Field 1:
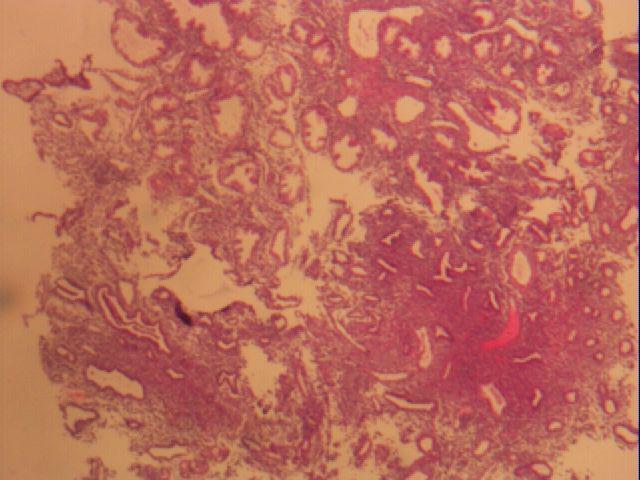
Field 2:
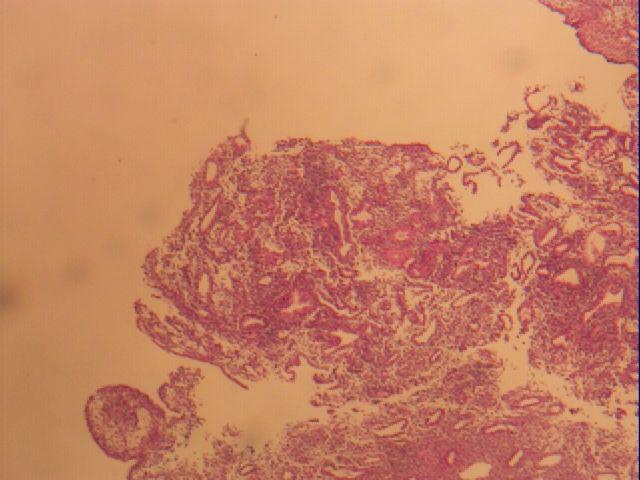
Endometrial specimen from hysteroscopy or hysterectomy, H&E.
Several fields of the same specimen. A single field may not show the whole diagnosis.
Impression: normal endometrium, secretory (luteal) phase.